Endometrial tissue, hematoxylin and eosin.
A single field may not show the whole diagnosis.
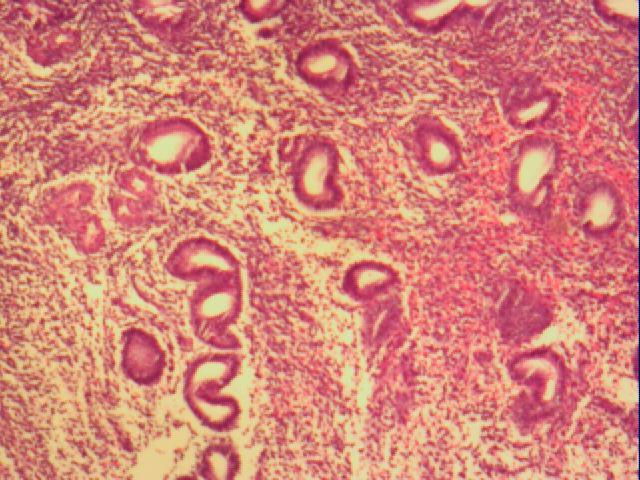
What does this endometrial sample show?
Endometrial polyp.